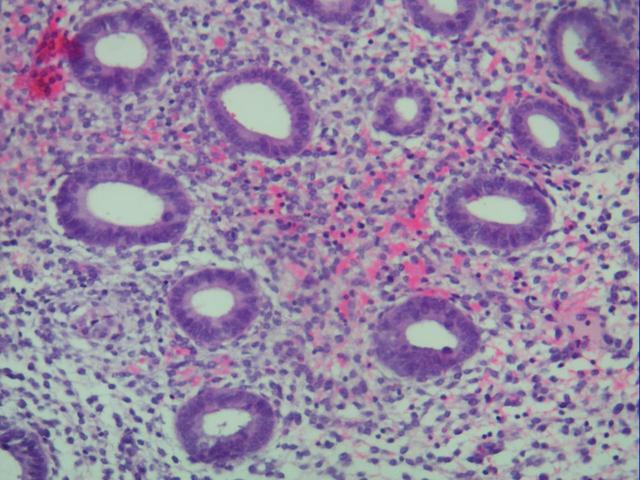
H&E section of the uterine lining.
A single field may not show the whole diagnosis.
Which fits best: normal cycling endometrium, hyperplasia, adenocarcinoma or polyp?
Normal cycling endometrium.
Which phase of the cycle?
Proliferative.